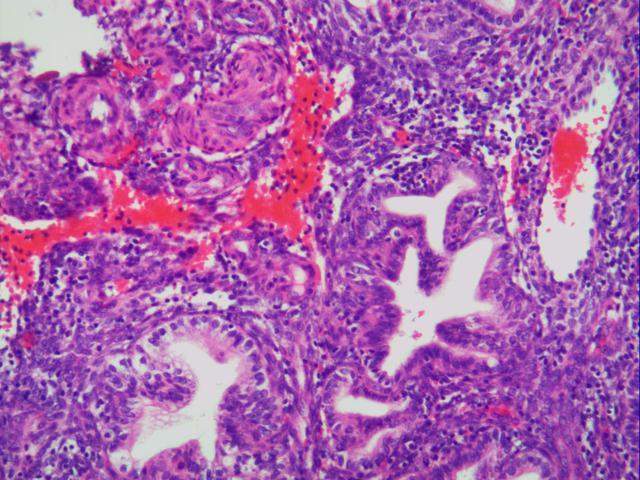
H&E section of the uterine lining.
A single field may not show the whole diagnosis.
Appearances are of an endometrial polyp.